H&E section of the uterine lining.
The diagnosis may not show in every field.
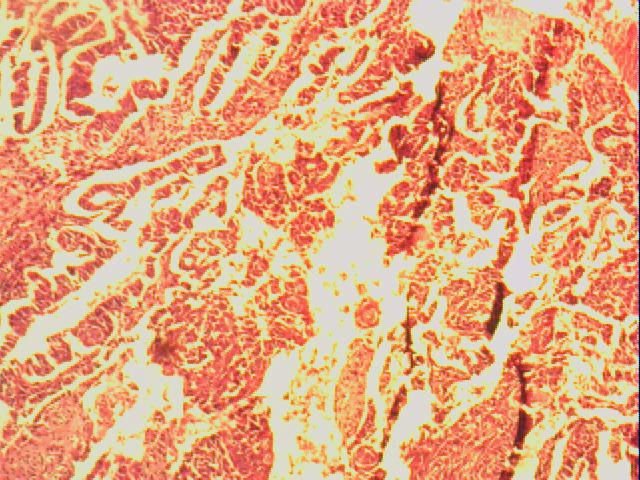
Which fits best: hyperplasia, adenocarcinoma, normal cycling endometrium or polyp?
Hyperplasia.
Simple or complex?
Complex.